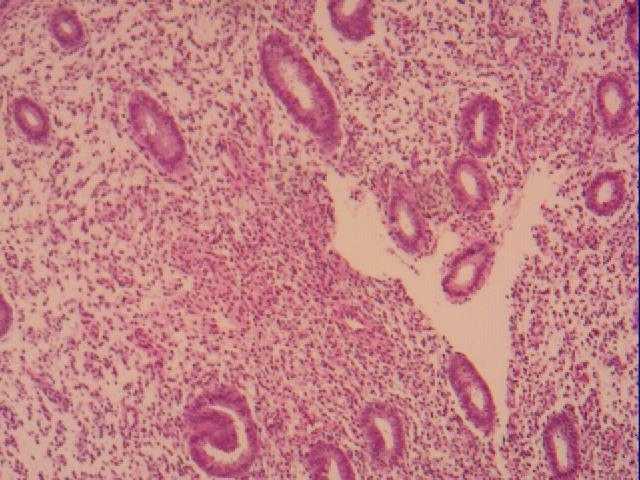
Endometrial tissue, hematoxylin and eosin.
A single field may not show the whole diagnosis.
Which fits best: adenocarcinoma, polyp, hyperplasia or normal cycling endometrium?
Polyp.